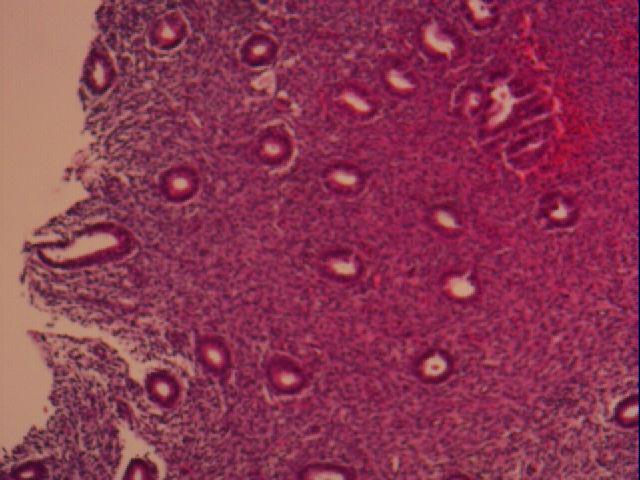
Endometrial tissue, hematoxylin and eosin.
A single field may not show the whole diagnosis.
Impression: normal proliferative endometrium.